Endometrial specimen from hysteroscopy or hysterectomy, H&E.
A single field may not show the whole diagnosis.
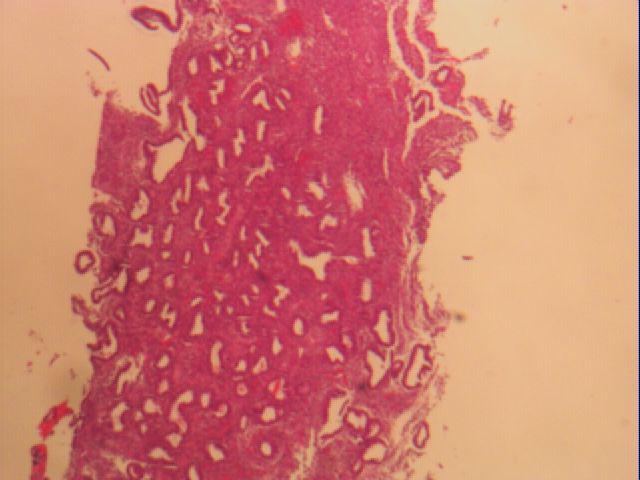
Impression: endometrial polyp.